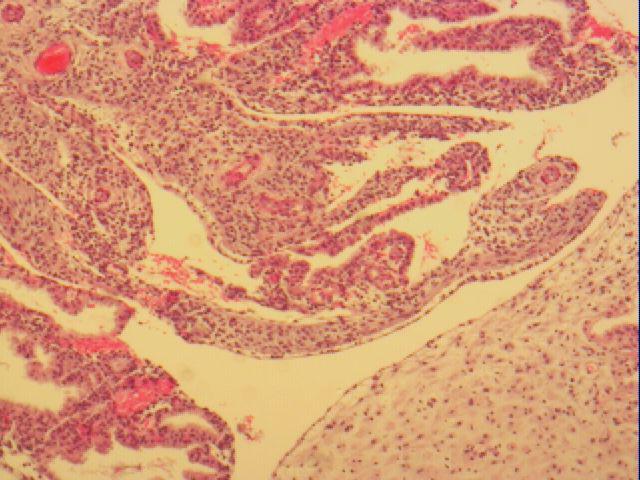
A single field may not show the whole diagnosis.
Endometrium, H&E.
Impression: normal secretory endometrium.